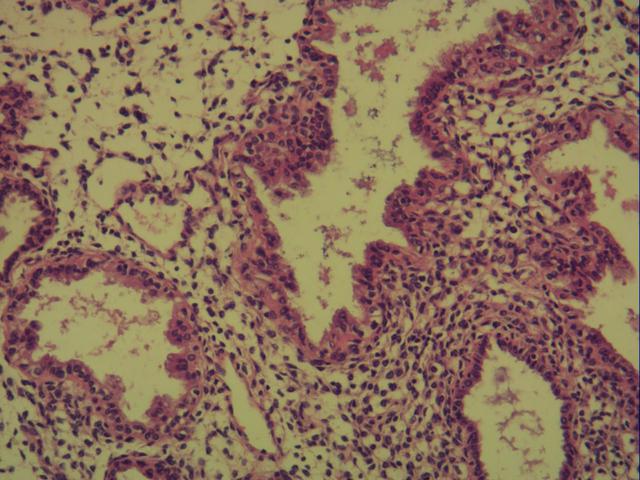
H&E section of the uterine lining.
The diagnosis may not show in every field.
Diagnosis: normal secretory endometrium.